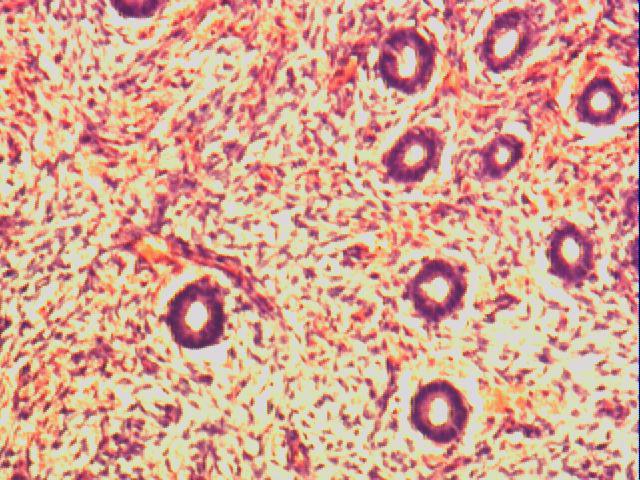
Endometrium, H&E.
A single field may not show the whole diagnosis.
Diagnosis: normal proliferative endometrium.